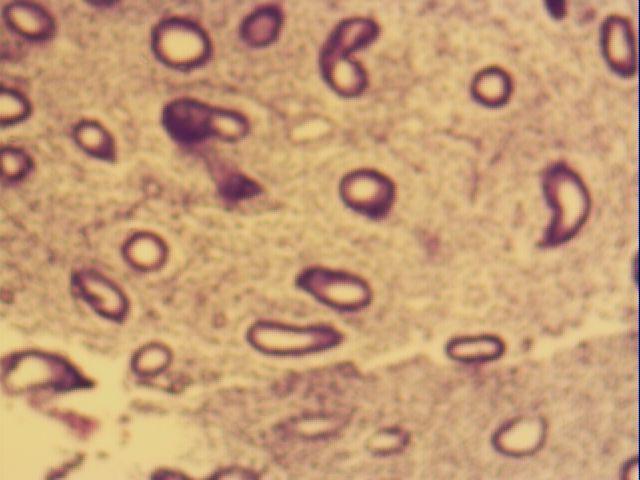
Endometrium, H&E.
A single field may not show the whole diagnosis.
Impression: normal proliferative endometrium.